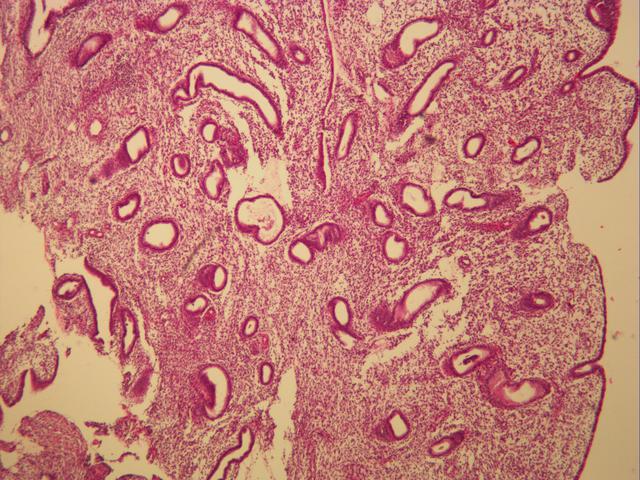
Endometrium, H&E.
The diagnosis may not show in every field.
The findings are those of normal proliferative endometrium.